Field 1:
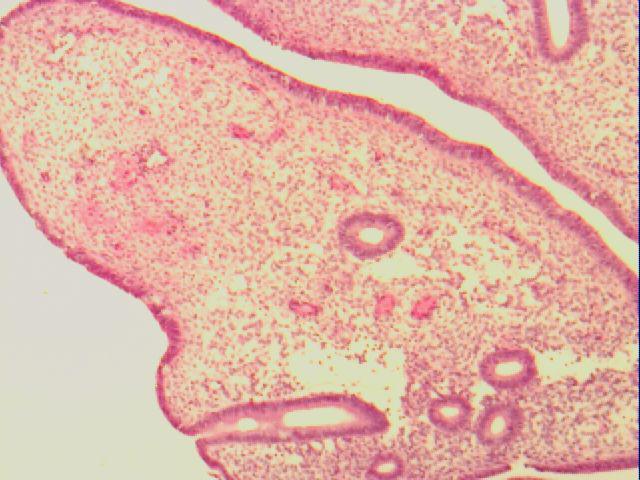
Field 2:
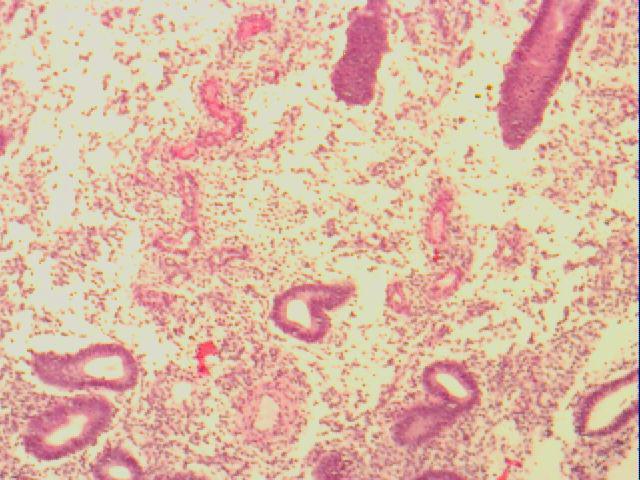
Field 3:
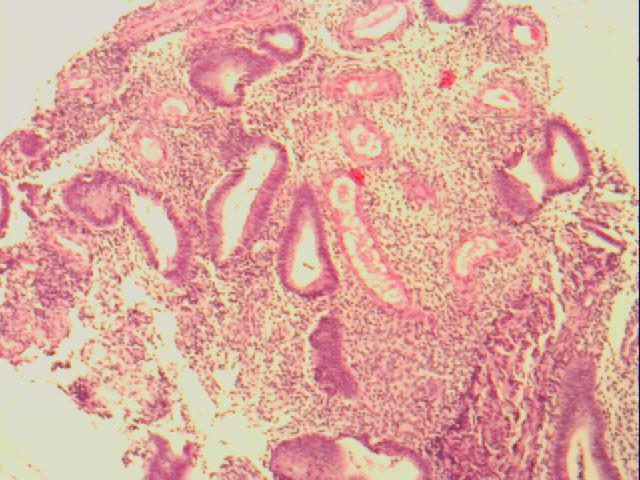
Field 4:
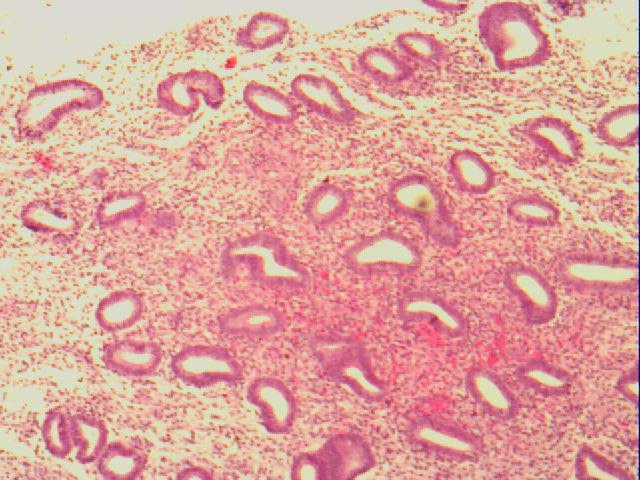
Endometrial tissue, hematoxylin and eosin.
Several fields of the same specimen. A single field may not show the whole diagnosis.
Diagnosis: endometrial polyp.